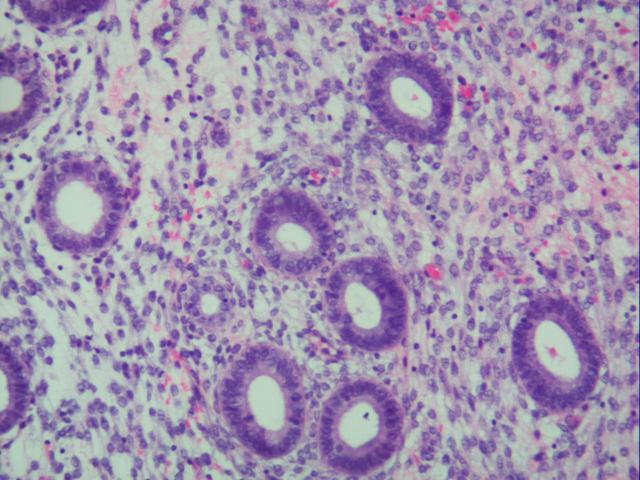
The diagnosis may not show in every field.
Endometrial specimen from hysteroscopy or hysterectomy, H&E.
The tissue shows proliferative-phase endometrium.